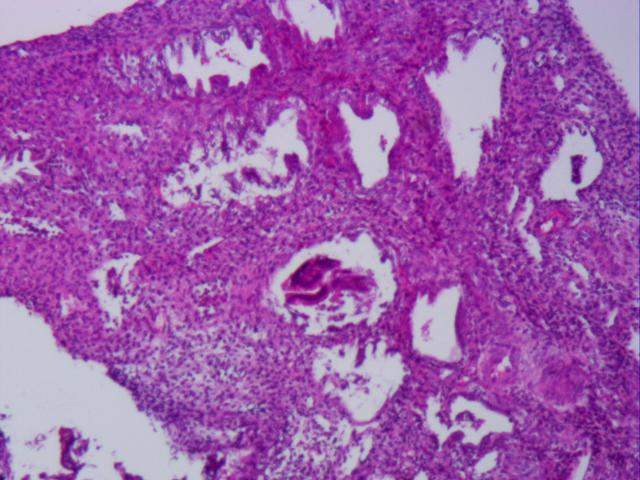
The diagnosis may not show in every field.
H&E section of the uterine lining.
Impression: secretory-phase endometrium.